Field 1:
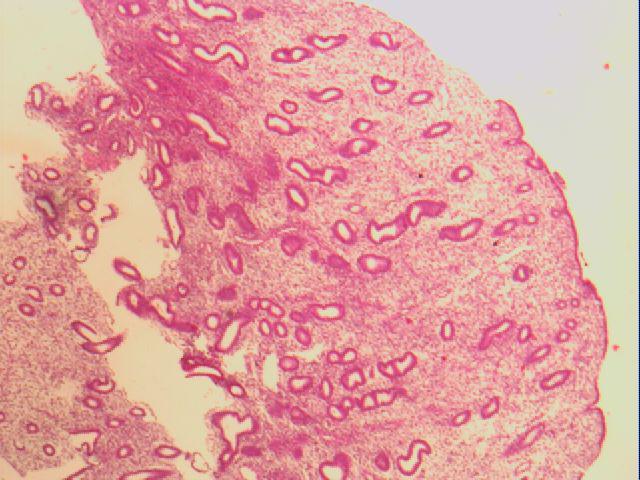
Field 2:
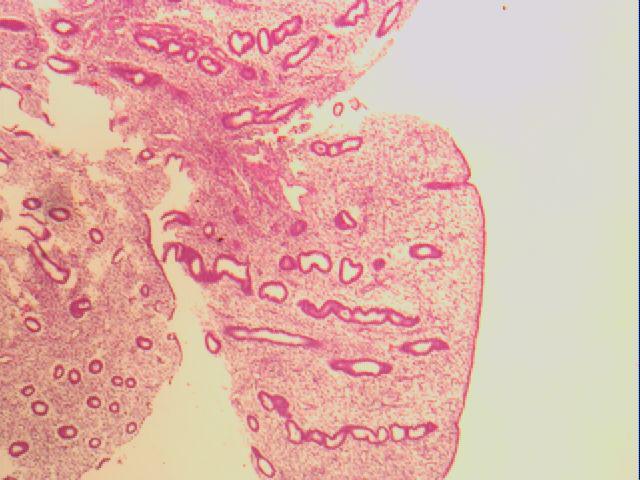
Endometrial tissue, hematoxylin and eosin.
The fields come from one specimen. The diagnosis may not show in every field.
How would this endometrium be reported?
Normal endometrium, proliferative (follicular) phase.